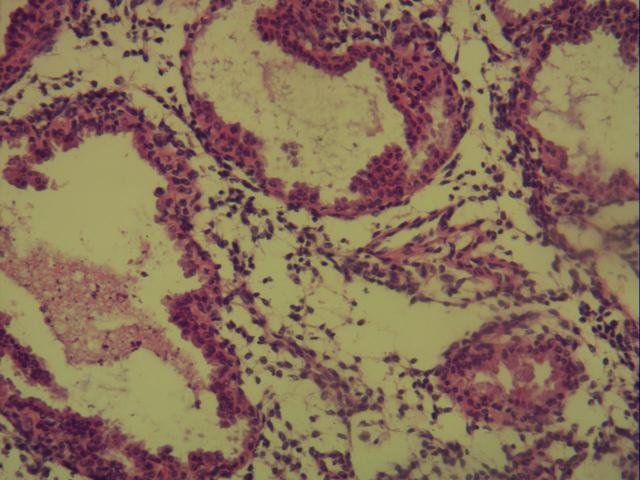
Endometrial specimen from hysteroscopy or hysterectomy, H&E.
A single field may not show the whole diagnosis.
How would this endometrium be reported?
Normal secretory endometrium.